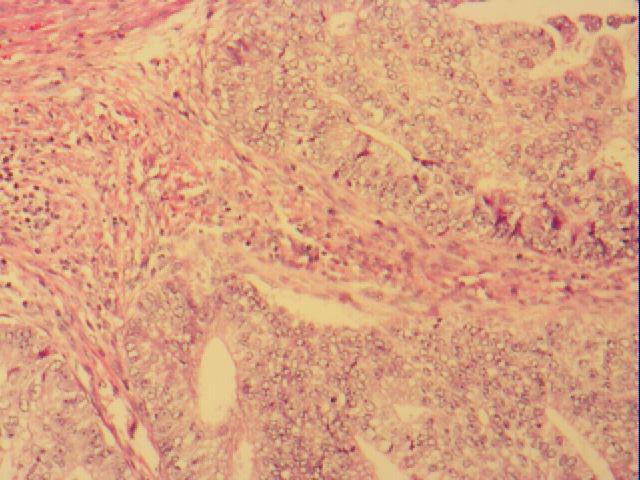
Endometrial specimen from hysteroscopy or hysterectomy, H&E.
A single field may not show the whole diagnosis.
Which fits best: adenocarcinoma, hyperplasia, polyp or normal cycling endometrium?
Adenocarcinoma.